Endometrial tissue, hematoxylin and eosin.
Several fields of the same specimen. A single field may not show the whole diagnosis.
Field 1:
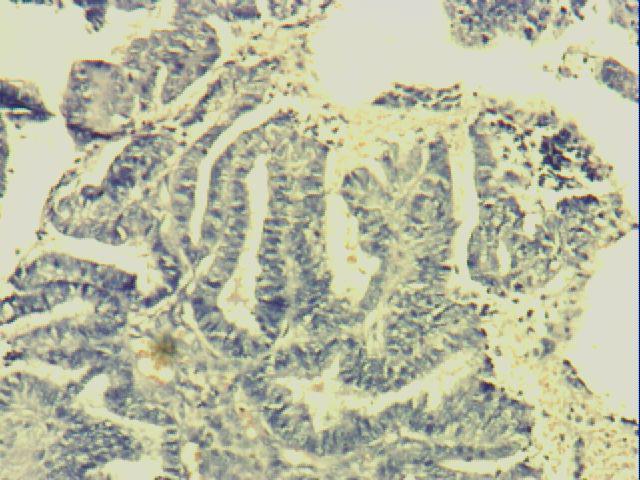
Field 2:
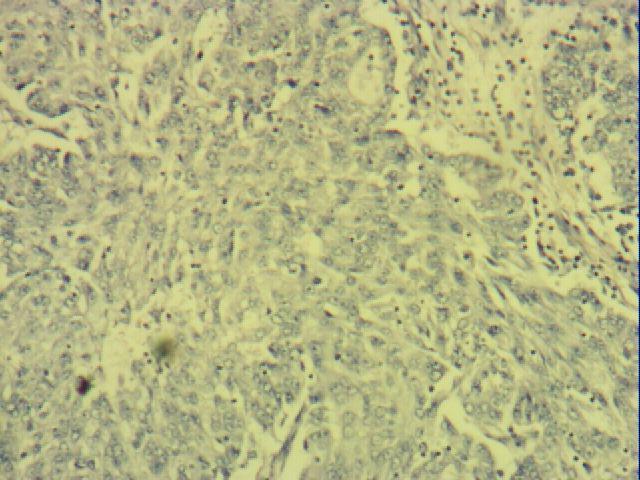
The tissue shows endometrial adenocarcinoma.